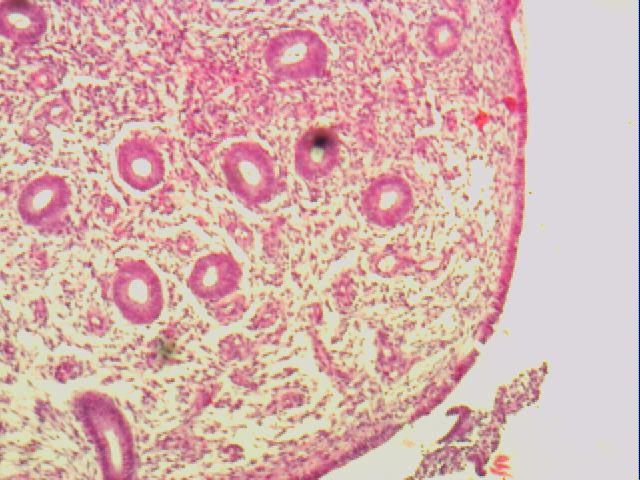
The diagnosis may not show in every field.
Endometrium, H&E.
Appearances are of normal endometrium, proliferative (follicular) phase.